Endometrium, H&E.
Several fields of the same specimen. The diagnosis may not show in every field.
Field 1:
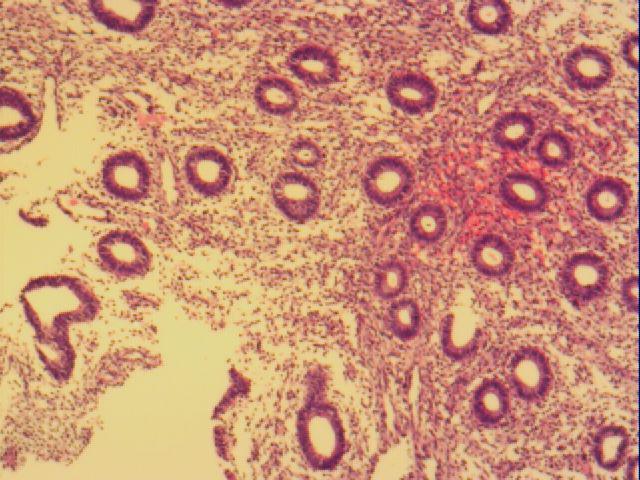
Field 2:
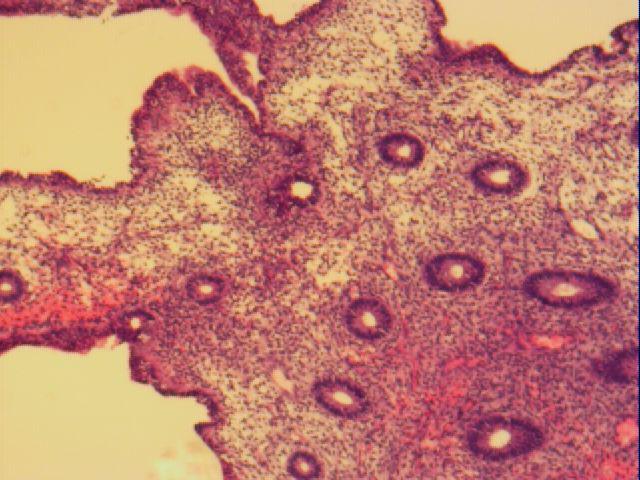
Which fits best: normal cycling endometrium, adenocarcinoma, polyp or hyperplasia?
Normal cycling endometrium.
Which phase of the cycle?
Proliferative.